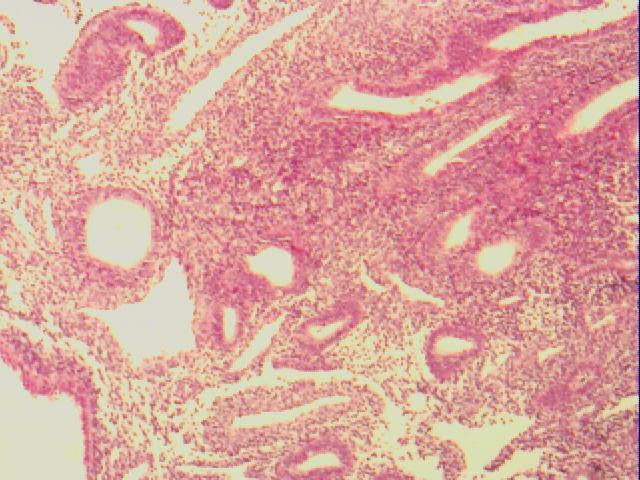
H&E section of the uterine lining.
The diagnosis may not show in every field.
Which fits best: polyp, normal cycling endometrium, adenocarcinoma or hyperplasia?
Polyp.